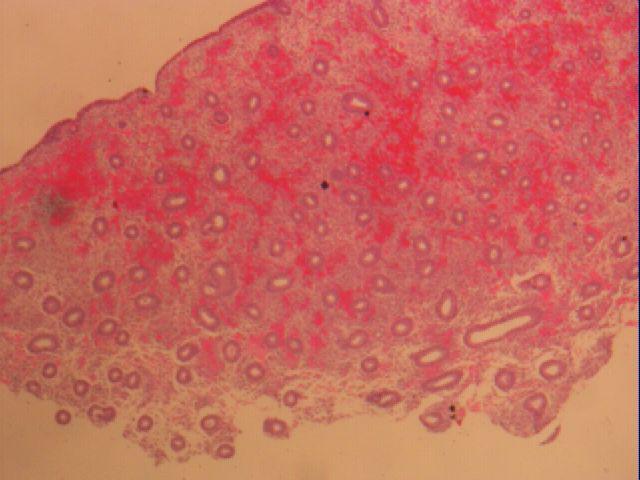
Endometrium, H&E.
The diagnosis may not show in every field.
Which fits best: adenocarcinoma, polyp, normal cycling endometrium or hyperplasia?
Polyp.